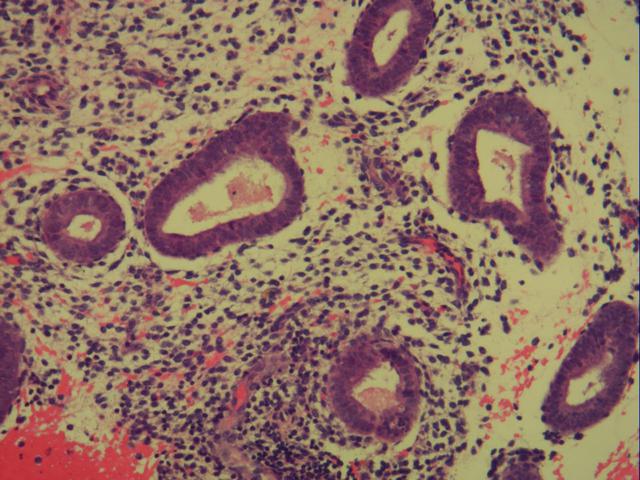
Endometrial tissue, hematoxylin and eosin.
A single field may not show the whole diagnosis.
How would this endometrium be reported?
Normal proliferative endometrium.